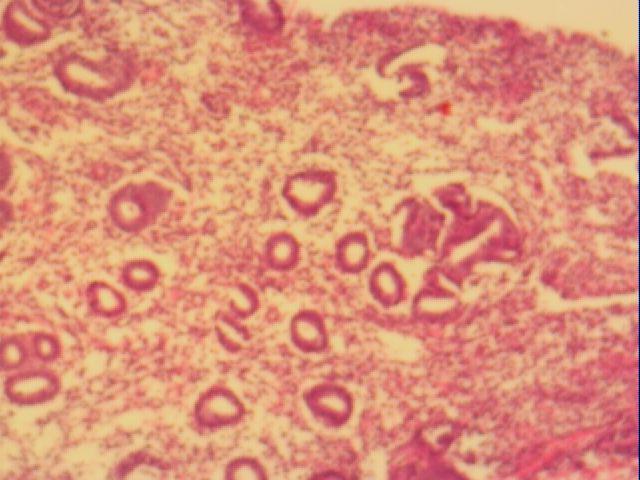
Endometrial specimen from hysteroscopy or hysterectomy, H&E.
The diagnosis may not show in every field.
Appearances are of normal proliferative endometrium.